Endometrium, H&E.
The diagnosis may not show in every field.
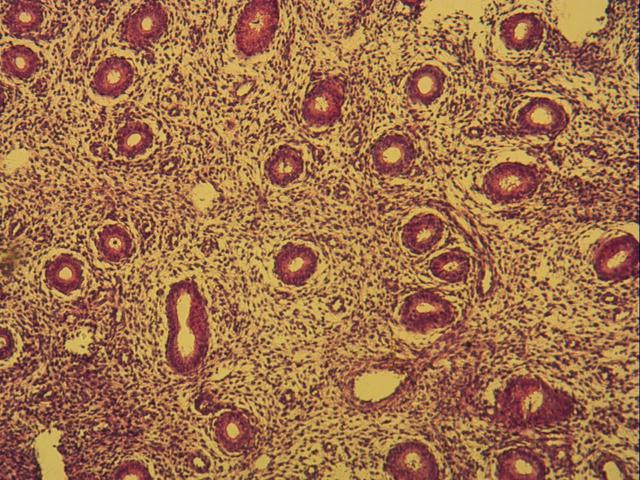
Impression: normal proliferative endometrium.